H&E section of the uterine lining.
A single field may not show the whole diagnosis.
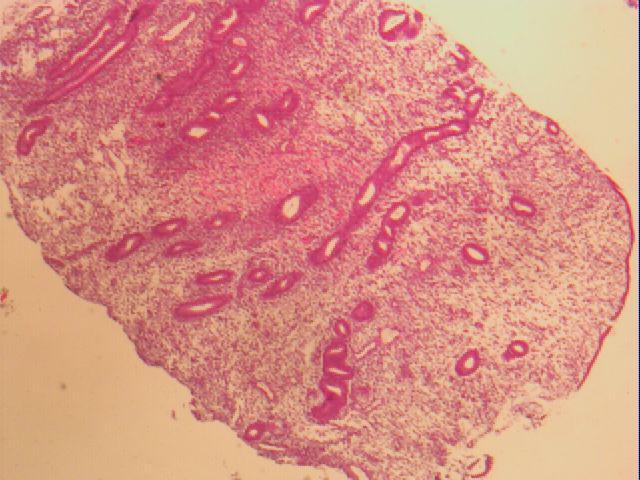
The findings are those of a benign endometrial polyp.